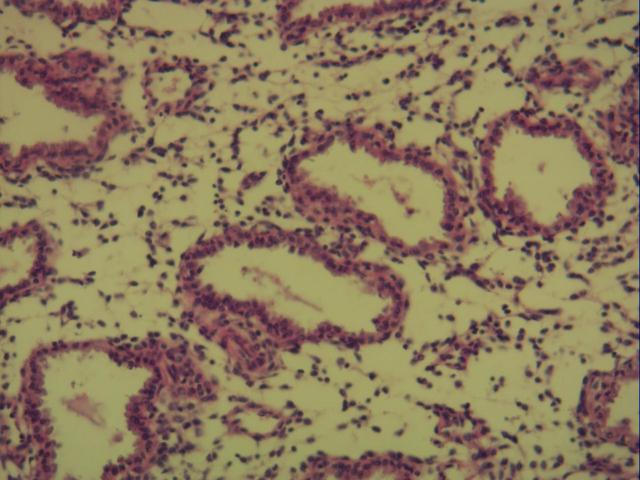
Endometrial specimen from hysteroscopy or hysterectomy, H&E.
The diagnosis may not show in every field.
Diagnosis: normal endometrium, secretory (luteal) phase.